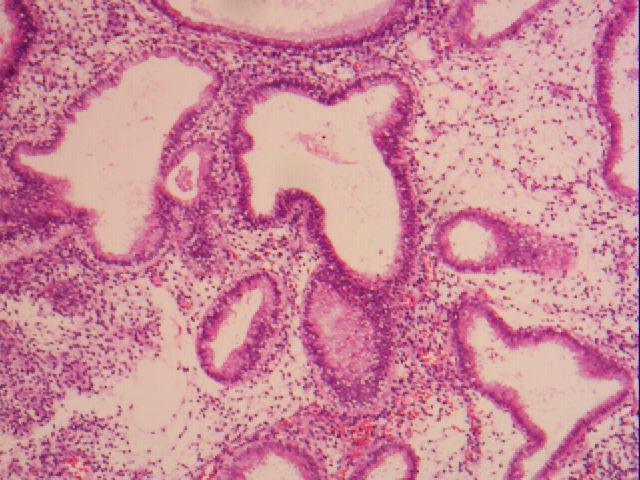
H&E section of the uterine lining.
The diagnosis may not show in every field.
The tissue shows secretory-phase endometrium.